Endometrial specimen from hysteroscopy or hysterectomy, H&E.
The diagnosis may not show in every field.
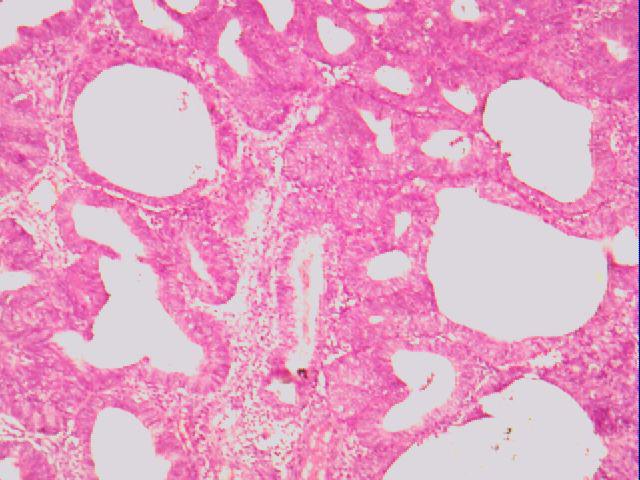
Diagnosis: endometrial hyperplasia, complex pattern.